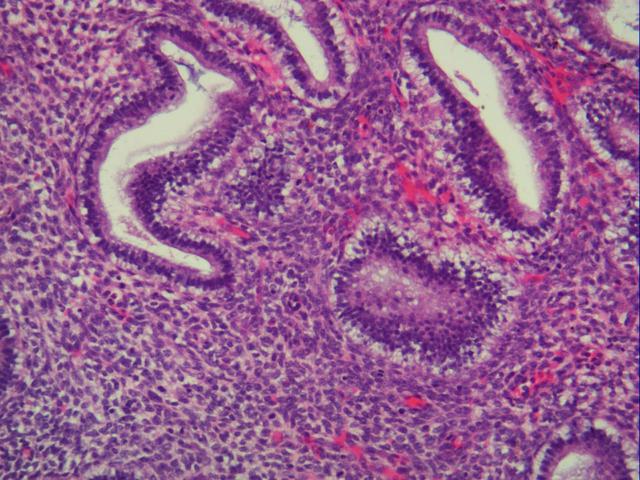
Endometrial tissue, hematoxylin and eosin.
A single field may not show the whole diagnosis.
The findings are those of normal endometrium, secretory (luteal) phase.